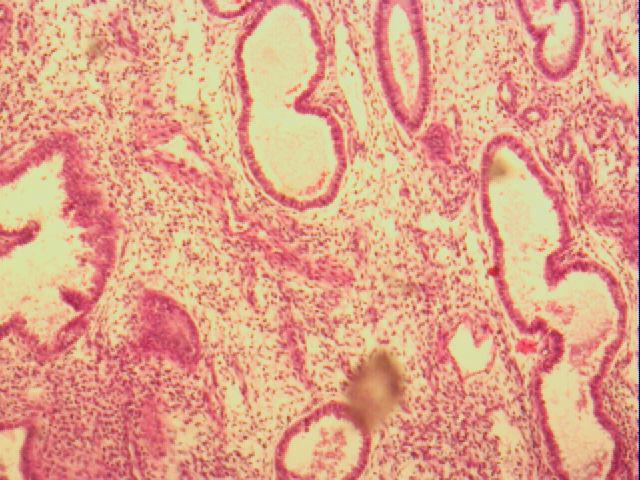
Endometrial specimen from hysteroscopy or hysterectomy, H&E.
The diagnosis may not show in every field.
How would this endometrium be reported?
Secretory-phase endometrium.